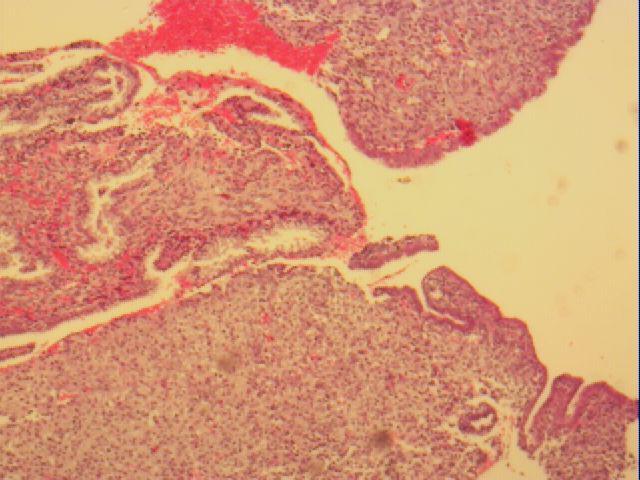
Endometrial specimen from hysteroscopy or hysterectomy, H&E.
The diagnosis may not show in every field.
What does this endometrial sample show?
Secretory-phase endometrium.